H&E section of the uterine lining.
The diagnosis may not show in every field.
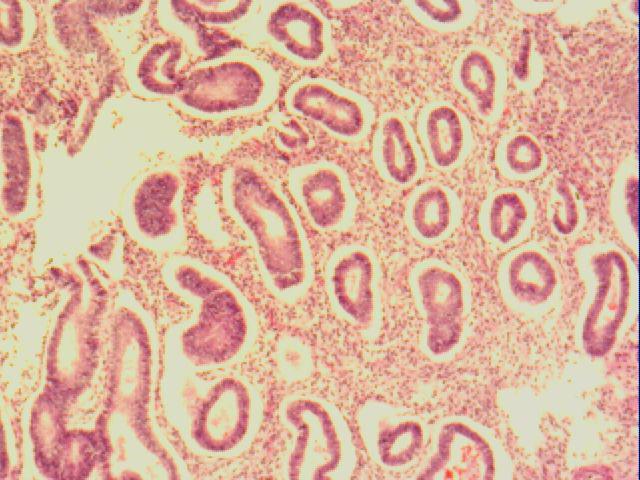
The tissue shows proliferative-phase endometrium.